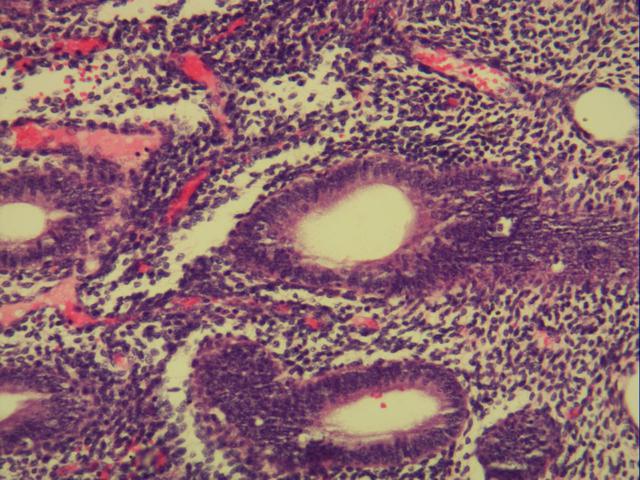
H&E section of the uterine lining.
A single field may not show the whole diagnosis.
Impression: benign endometrial polyp.